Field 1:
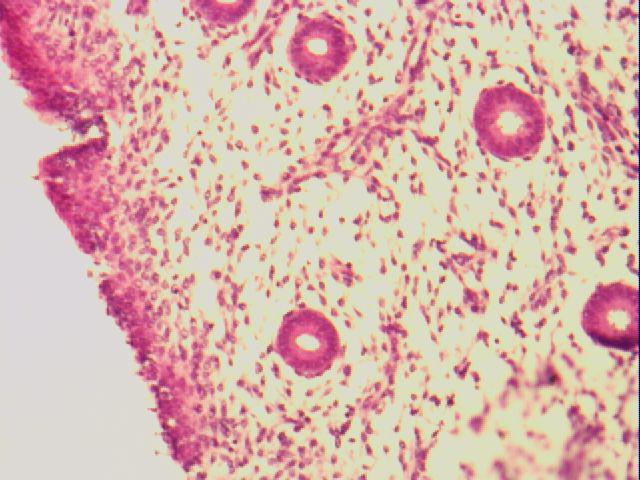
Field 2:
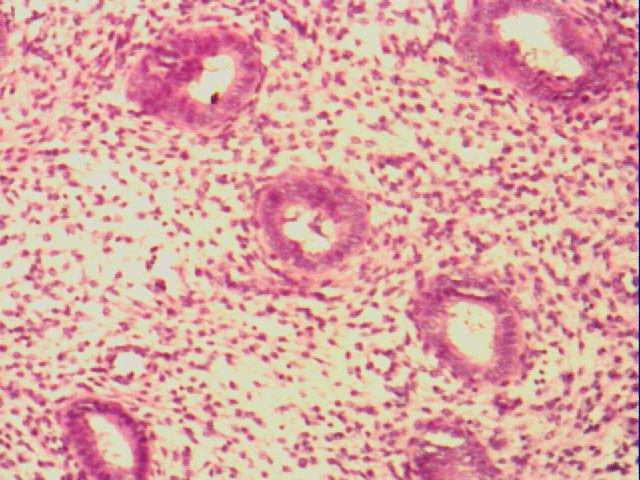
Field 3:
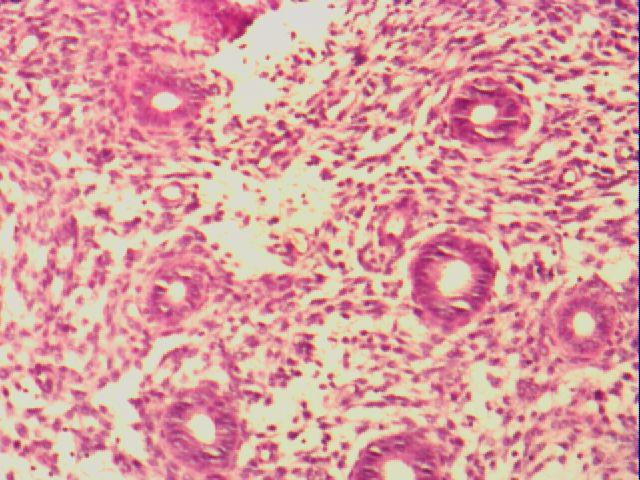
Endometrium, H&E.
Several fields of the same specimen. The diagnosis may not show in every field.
Diagnosis: proliferative-phase endometrium.